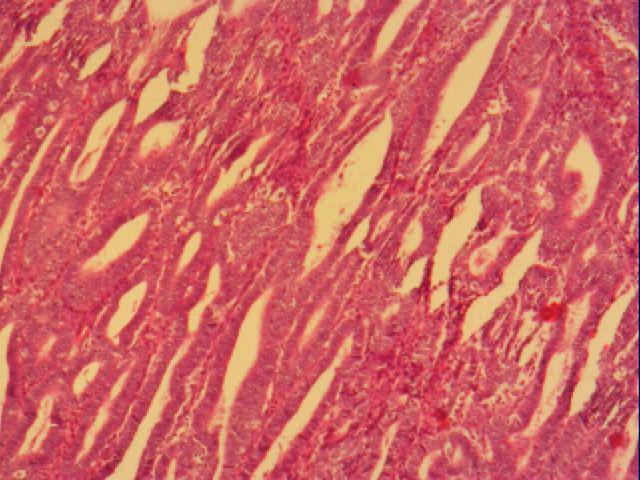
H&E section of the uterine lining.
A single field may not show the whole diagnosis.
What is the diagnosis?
Adenocarcinoma of the endometrium.